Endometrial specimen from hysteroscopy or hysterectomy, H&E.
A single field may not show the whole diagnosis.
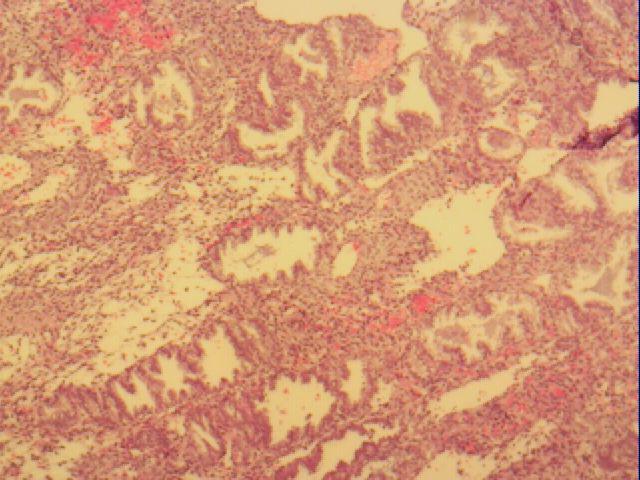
Impression: normal endometrium, secretory (luteal) phase.